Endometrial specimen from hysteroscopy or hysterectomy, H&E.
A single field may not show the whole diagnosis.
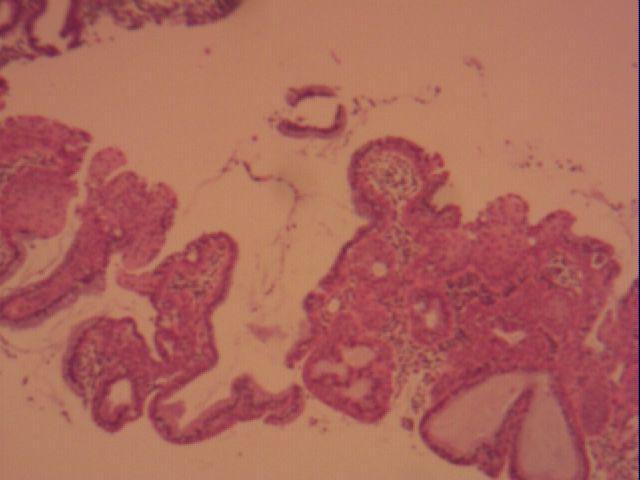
Appearances are of a piece of endocervix.